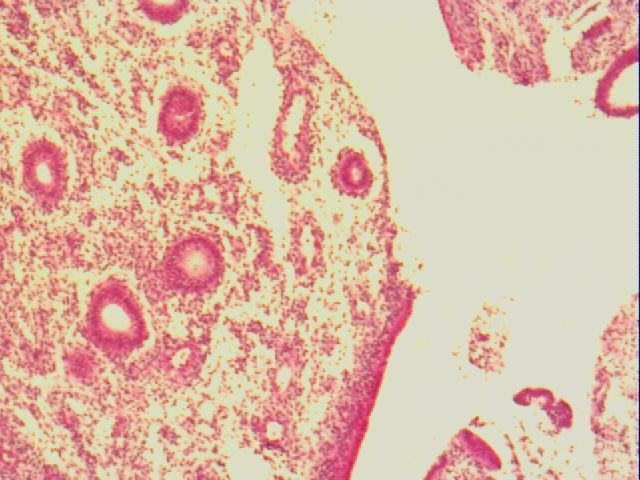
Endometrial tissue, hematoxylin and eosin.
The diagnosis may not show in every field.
Diagnosis: normal endometrium, proliferative (follicular) phase.